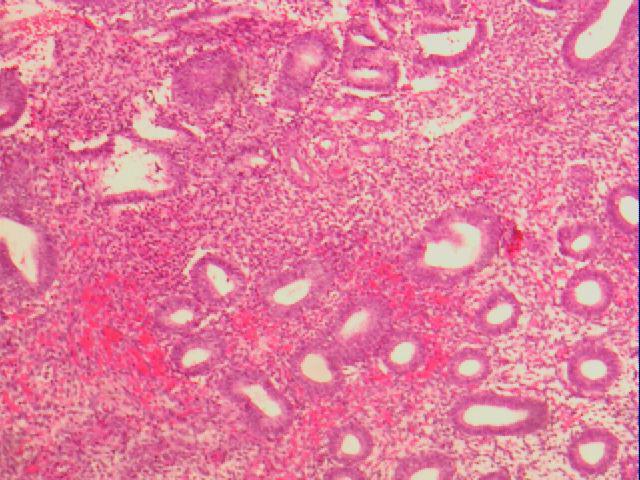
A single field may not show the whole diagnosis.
H&E section of the uterine lining.
Diagnosis: proliferative-phase endometrium.